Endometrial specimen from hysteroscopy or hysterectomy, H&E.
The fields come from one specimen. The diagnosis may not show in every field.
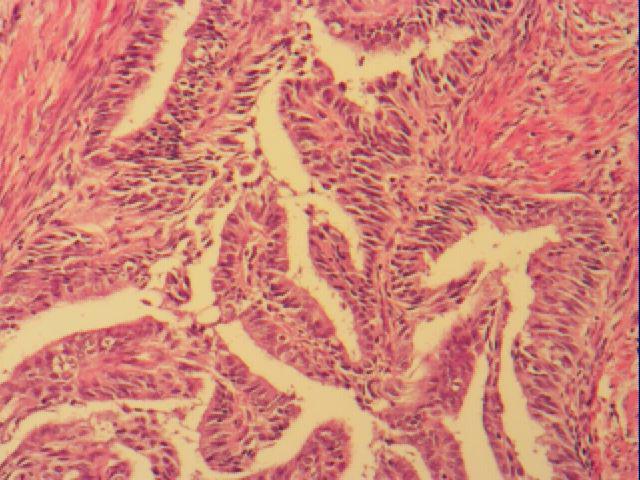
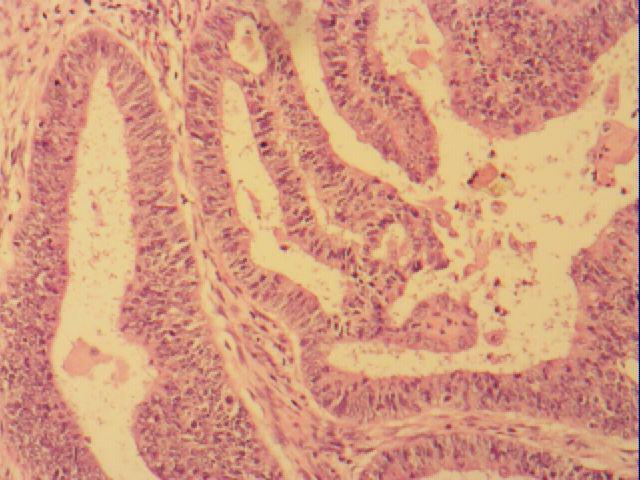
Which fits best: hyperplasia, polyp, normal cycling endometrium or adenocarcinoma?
Adenocarcinoma.